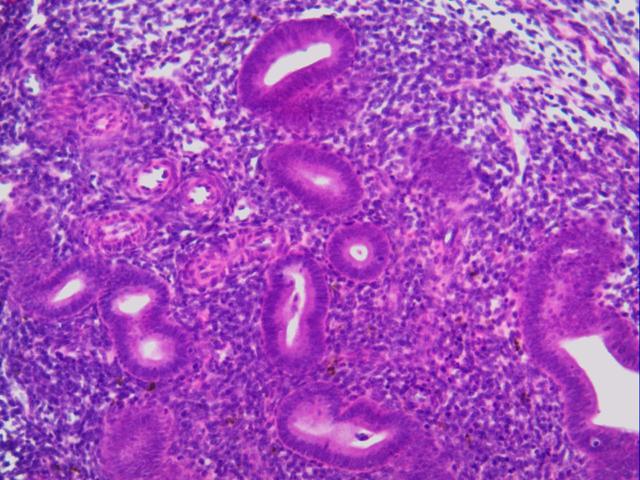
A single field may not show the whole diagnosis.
Endometrium, H&E.
The findings are those of a benign endometrial polyp.